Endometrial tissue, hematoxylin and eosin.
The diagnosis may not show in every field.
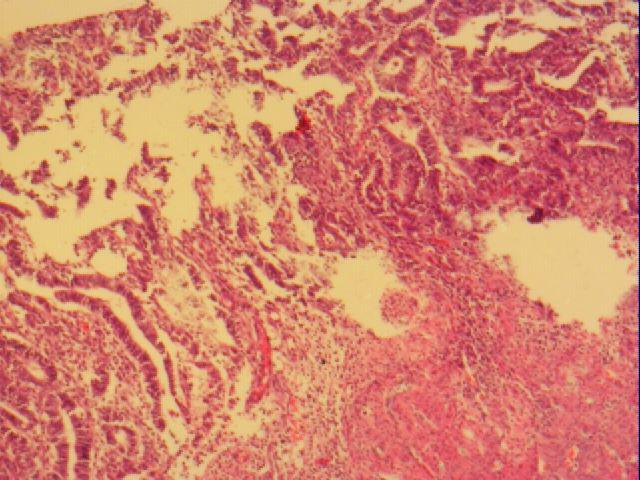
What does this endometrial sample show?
Endometrial adenocarcinoma.